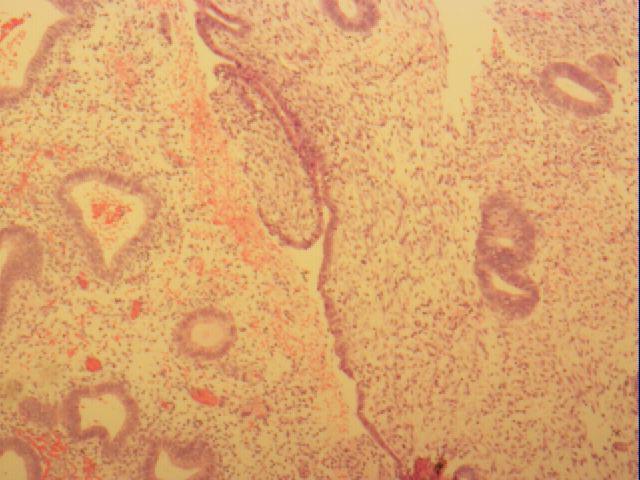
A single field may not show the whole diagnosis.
Endometrial tissue, hematoxylin and eosin.
The findings are those of proliferative-phase endometrium.